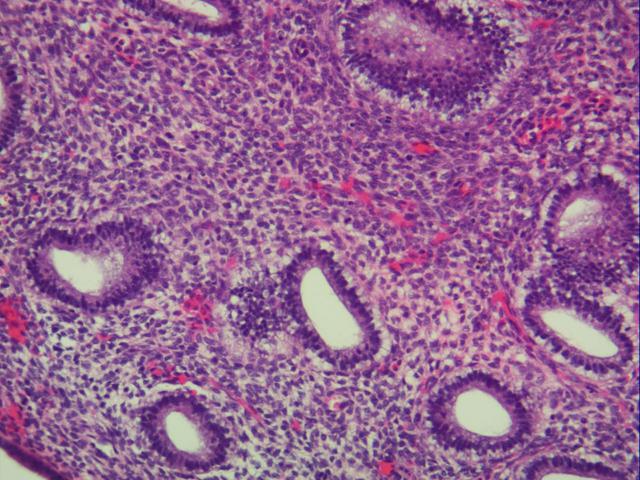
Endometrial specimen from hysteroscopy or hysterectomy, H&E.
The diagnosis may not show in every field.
The tissue shows normal secretory endometrium.